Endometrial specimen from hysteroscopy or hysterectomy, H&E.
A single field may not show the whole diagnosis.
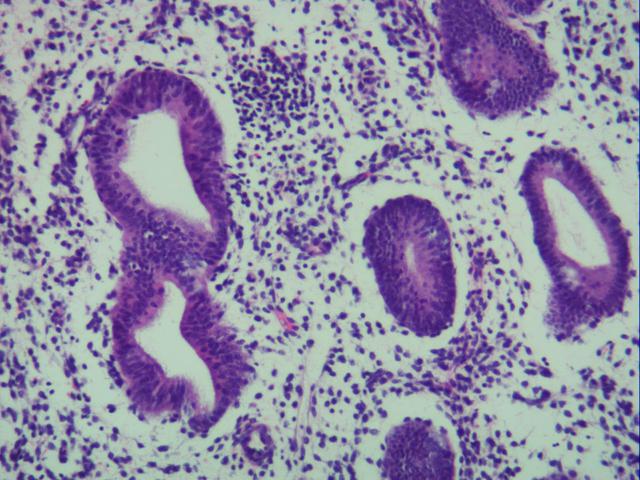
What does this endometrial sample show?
Normal proliferative endometrium.